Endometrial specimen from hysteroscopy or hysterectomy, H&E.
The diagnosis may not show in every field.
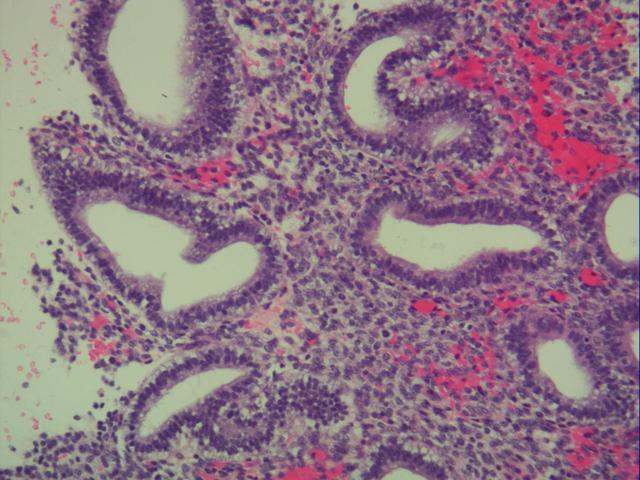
The tissue shows normal endometrium, secretory (luteal) phase.